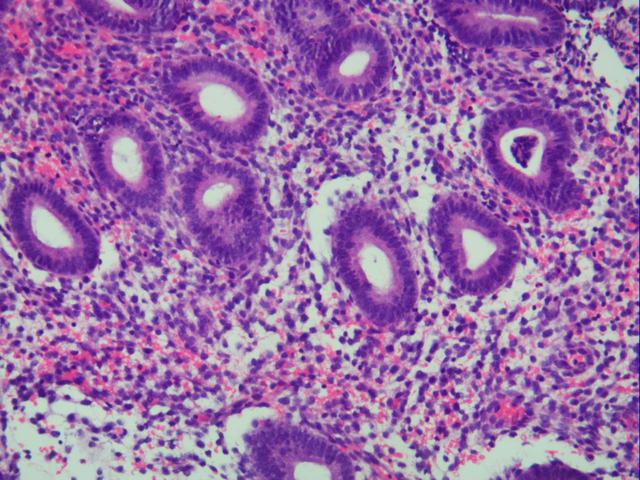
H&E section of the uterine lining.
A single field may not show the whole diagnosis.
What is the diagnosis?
Normal endometrium, proliferative (follicular) phase.